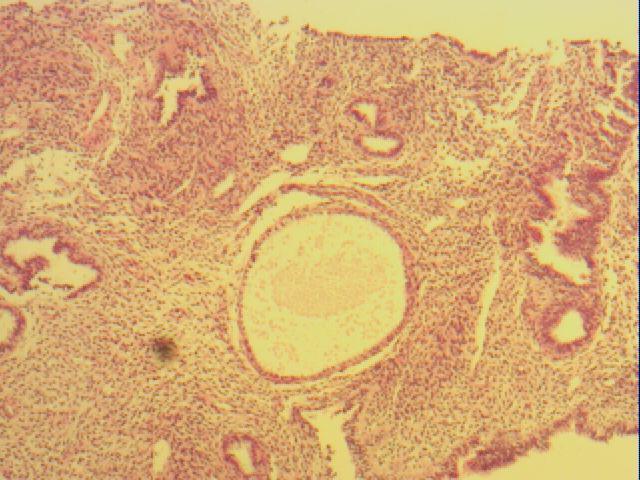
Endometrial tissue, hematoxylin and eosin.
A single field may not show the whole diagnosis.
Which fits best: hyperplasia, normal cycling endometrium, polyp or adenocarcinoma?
Polyp.